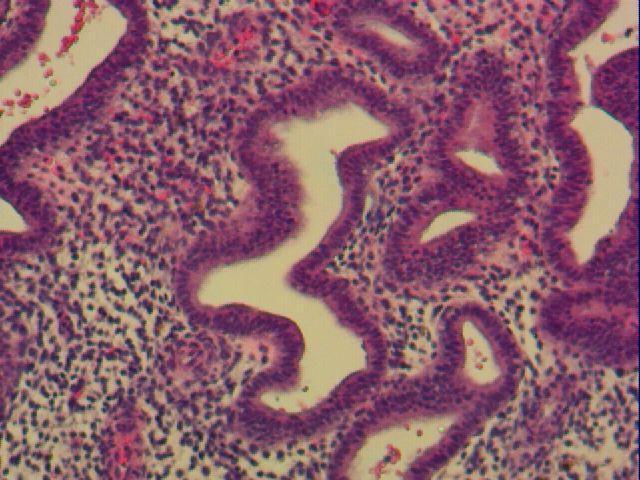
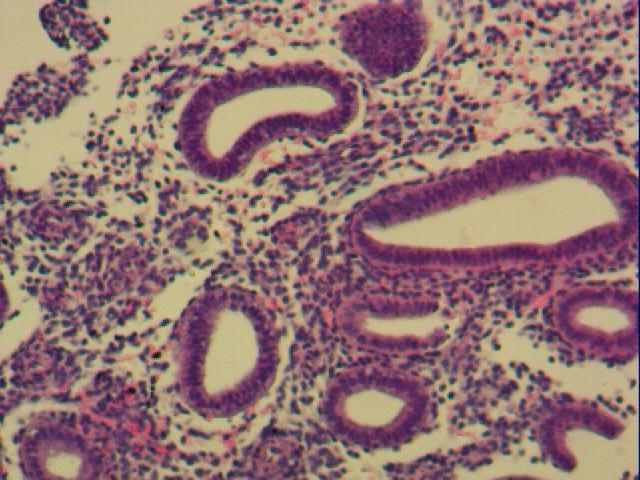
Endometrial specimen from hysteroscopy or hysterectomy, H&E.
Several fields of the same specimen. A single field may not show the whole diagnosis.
Impression: normal endometrium, secretory (luteal) phase.